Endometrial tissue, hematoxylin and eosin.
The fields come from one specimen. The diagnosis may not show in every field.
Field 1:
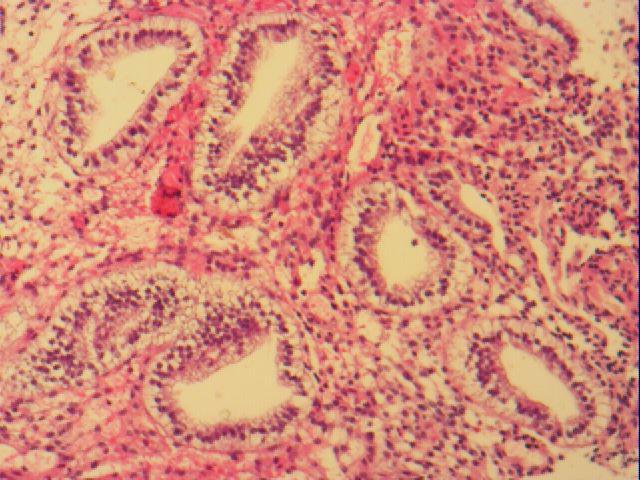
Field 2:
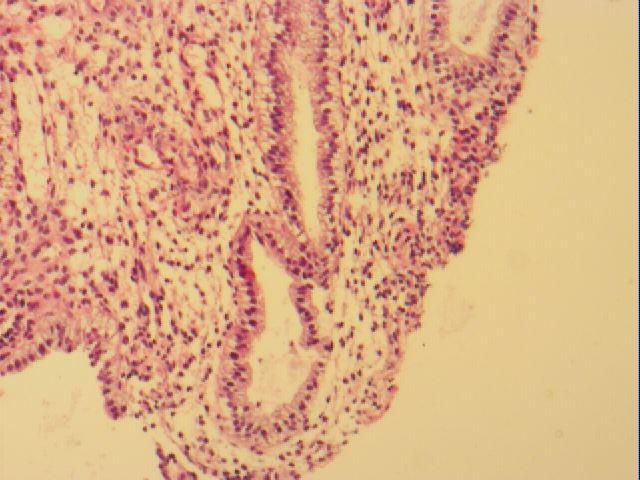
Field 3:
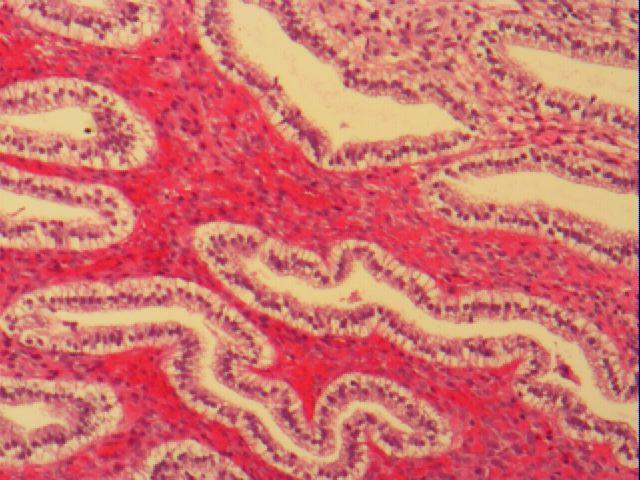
Impression: secretory-phase endometrium.